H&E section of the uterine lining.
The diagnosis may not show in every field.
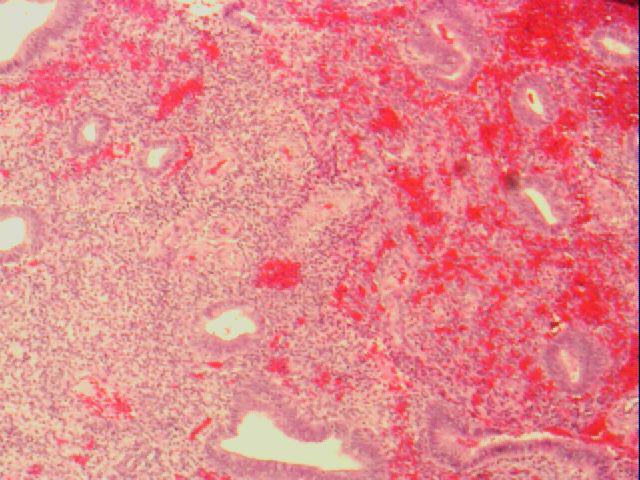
Impression: endometrial polyp.